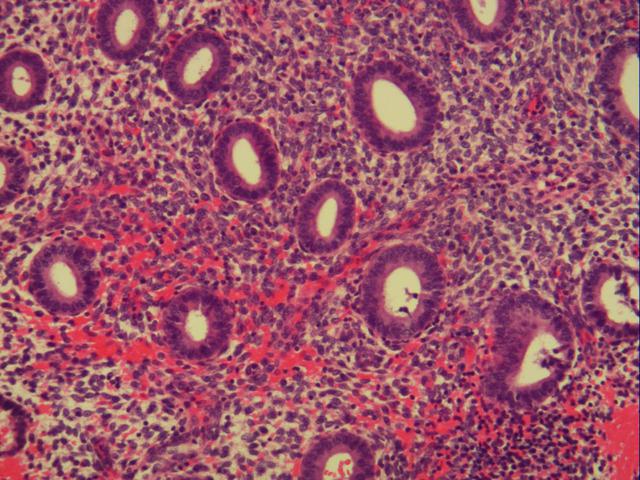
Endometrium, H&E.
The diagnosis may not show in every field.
The findings are those of normal endometrium, proliferative (follicular) phase.